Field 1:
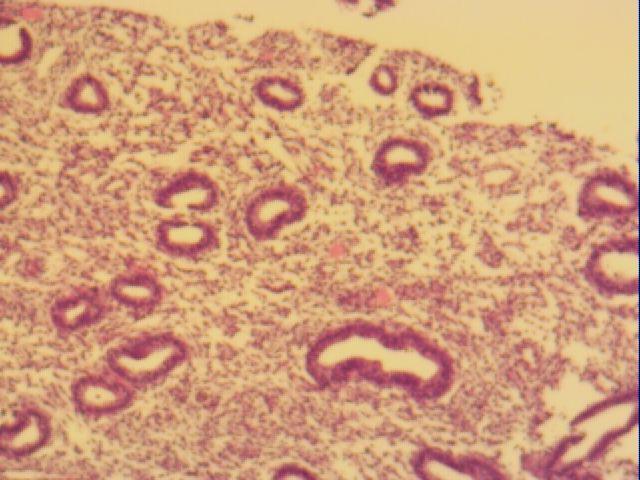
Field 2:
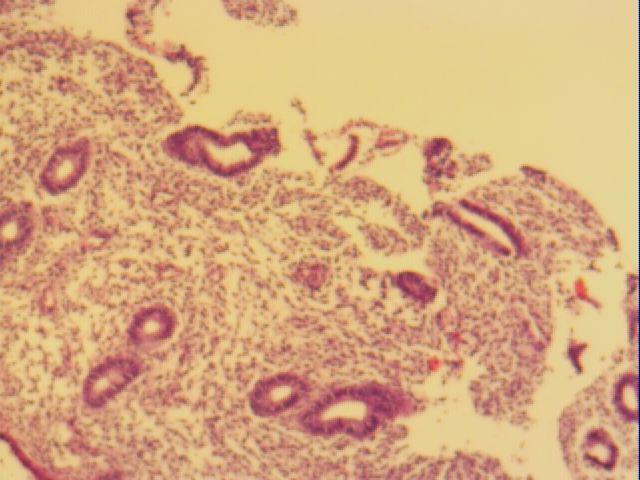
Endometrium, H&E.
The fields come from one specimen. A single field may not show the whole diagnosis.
The tissue shows normal endometrium, proliferative (follicular) phase.